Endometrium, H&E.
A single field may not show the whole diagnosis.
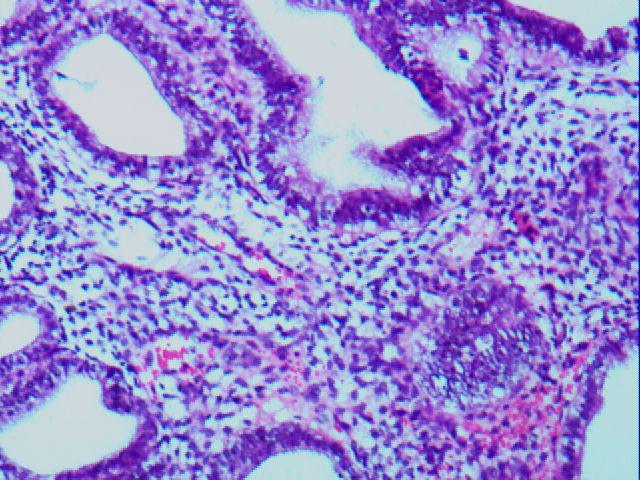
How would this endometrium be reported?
Normal endometrium, secretory (luteal) phase.